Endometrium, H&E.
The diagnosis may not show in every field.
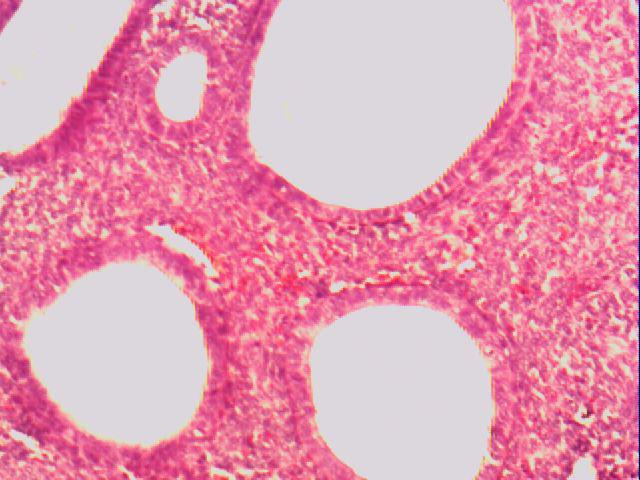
The findings are those of a polyp or a disordered proliferative pattern.